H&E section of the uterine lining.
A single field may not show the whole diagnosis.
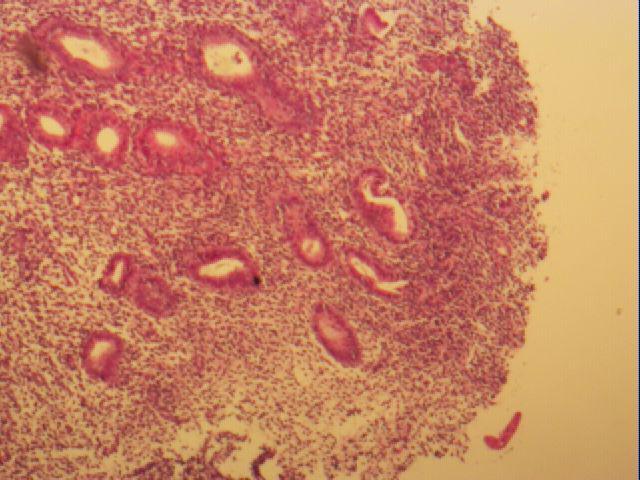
Impression: normal endometrium, proliferative (follicular) phase.